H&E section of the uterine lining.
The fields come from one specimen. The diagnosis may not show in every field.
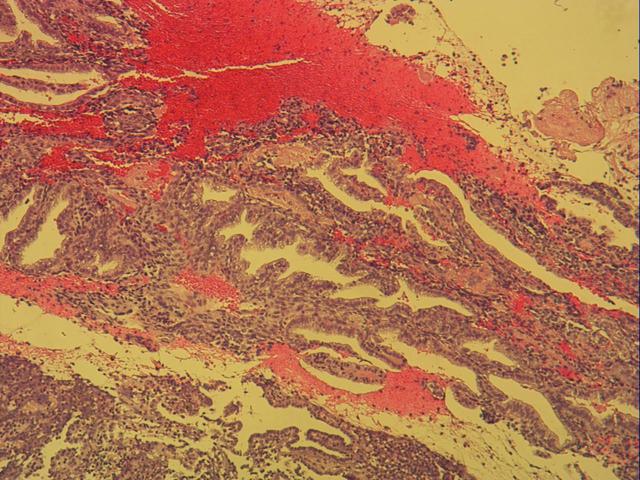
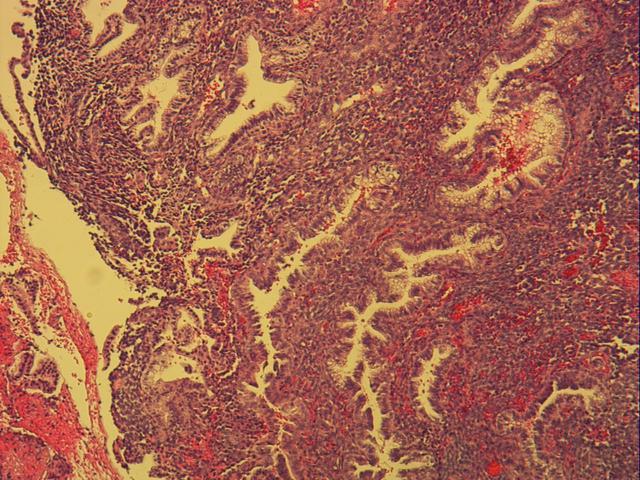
Diagnosis: normal secretory endometrium.